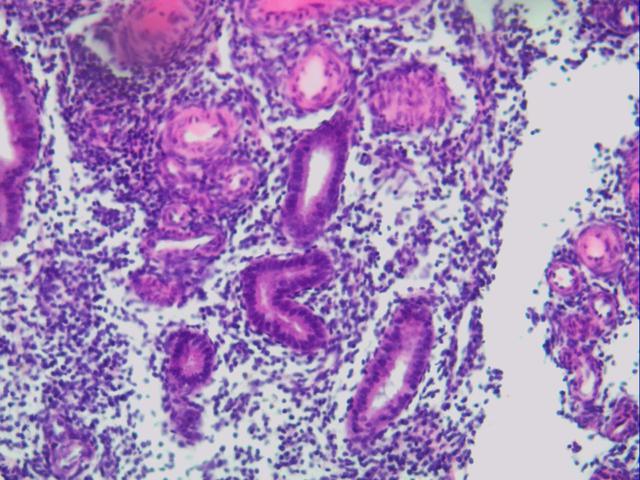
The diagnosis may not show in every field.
Endometrial specimen from hysteroscopy or hysterectomy, H&E.
Impression: benign endometrial polyp.